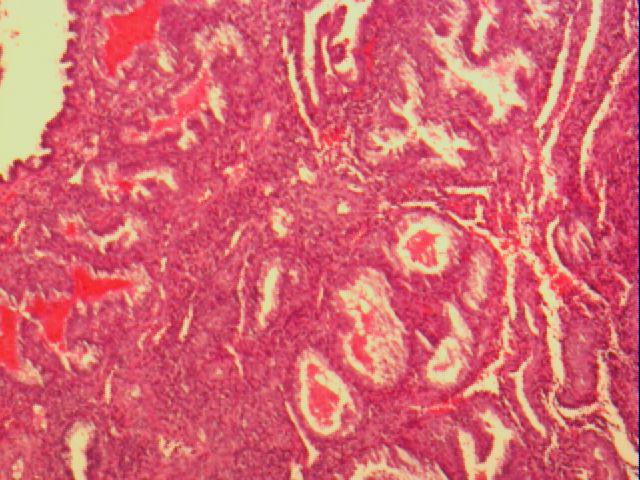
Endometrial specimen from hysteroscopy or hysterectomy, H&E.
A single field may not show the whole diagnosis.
Diagnosis: normal endometrium, secretory (luteal) phase.